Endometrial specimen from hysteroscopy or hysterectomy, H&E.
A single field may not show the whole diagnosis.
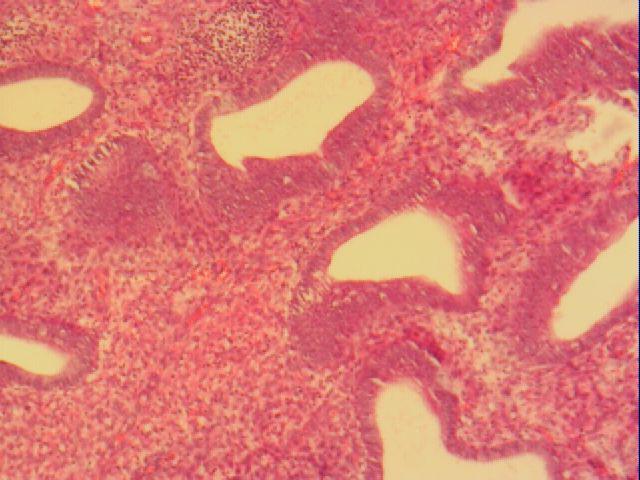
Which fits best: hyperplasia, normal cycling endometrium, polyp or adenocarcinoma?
Polyp.